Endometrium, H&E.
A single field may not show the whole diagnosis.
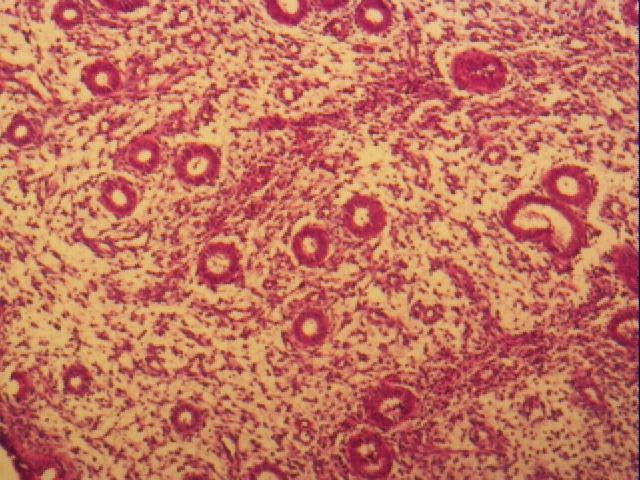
Impression: normal endometrium, proliferative (follicular) phase.